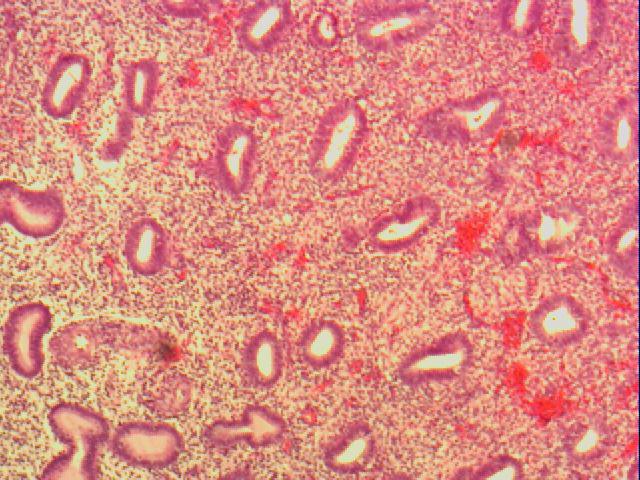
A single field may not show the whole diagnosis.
Endometrial tissue, hematoxylin and eosin.
Diagnosis: endometrial polyp.